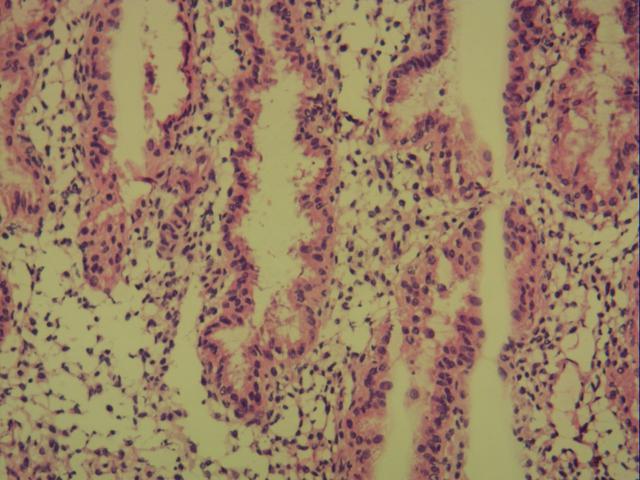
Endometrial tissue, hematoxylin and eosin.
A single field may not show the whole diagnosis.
The findings are those of normal endometrium, secretory (luteal) phase.